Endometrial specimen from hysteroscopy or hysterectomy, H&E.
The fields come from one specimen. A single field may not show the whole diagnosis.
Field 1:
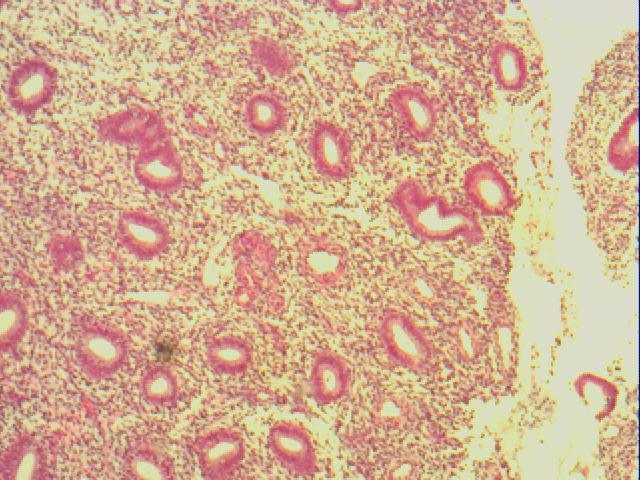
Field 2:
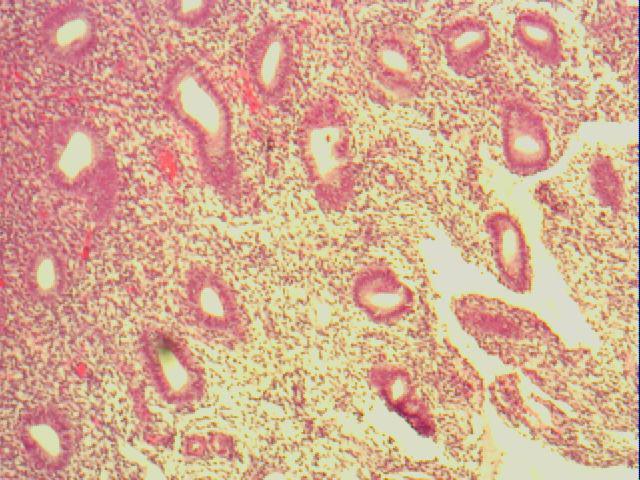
Appearances are of an endometrial polyp.